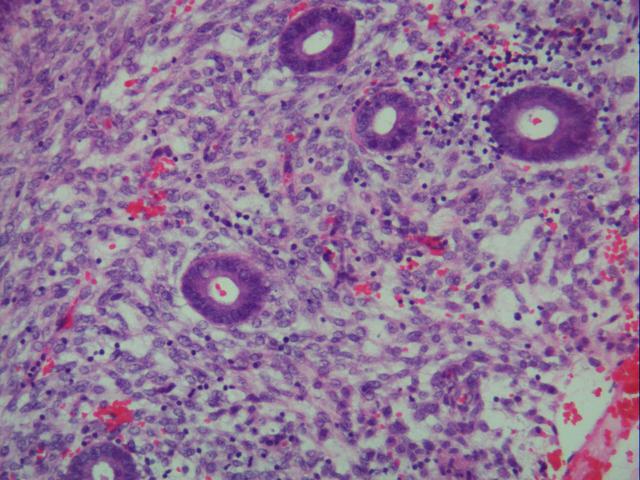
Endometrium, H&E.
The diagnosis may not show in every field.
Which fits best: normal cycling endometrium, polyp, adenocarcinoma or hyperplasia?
Normal cycling endometrium.
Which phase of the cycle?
Proliferative.